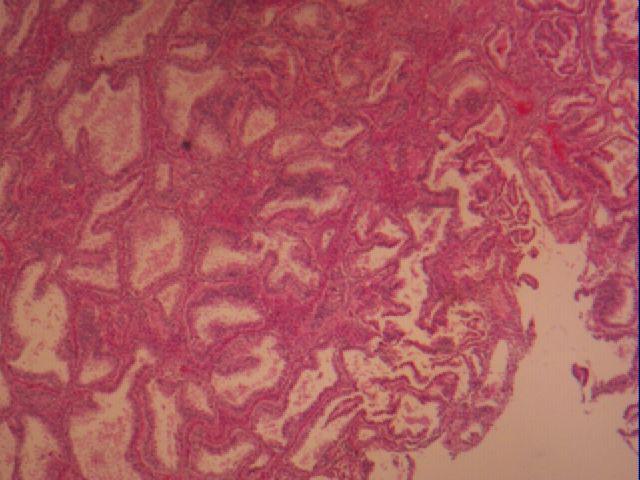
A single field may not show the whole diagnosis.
Endometrial specimen from hysteroscopy or hysterectomy, H&E.
Appearances are of normal secretory endometrium.